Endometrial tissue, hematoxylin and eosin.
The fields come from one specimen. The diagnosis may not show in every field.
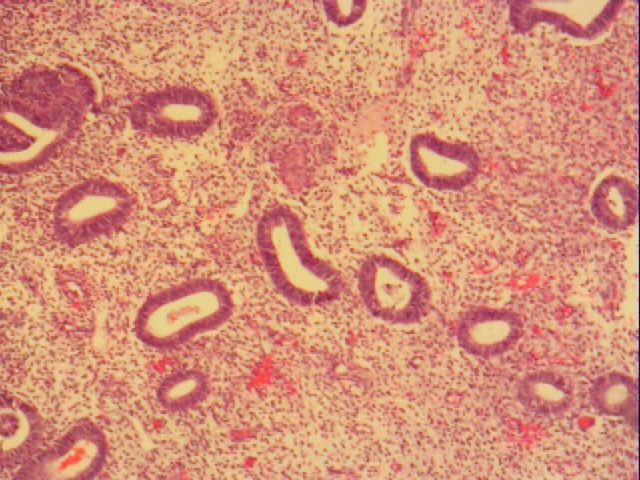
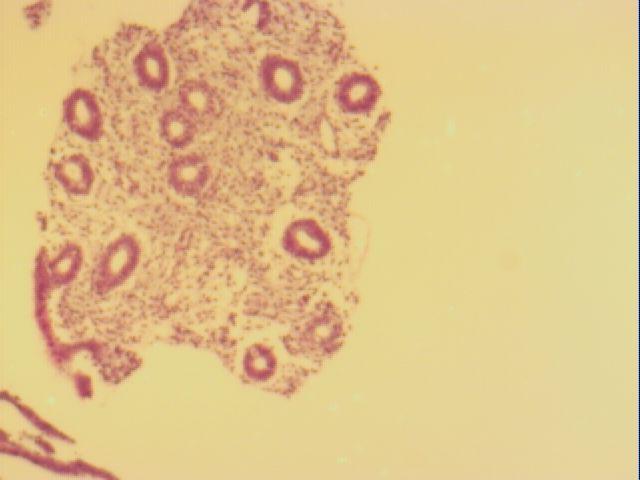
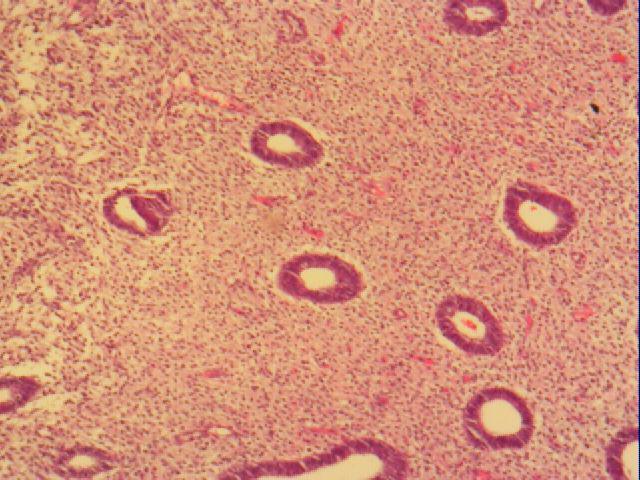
The tissue shows normal endometrium, proliferative (follicular) phase.